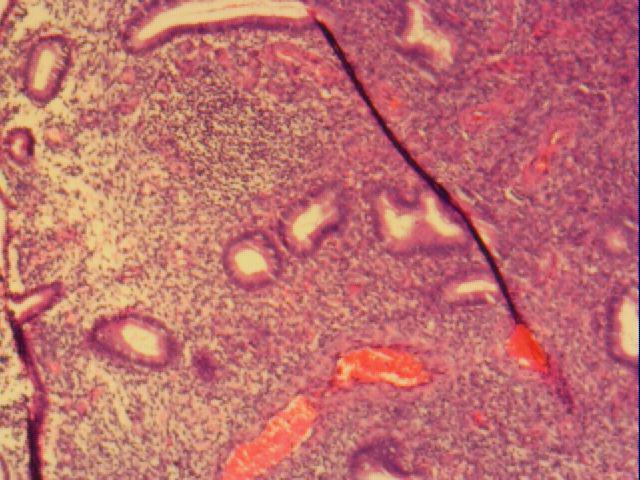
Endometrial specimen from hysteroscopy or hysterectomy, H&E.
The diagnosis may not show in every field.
Impression: benign endometrial polyp.